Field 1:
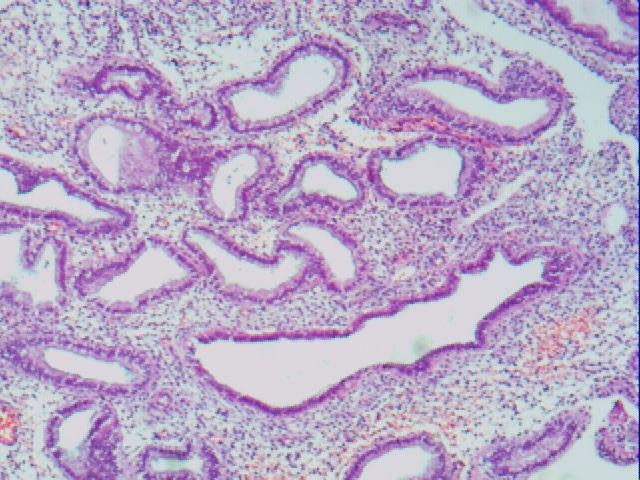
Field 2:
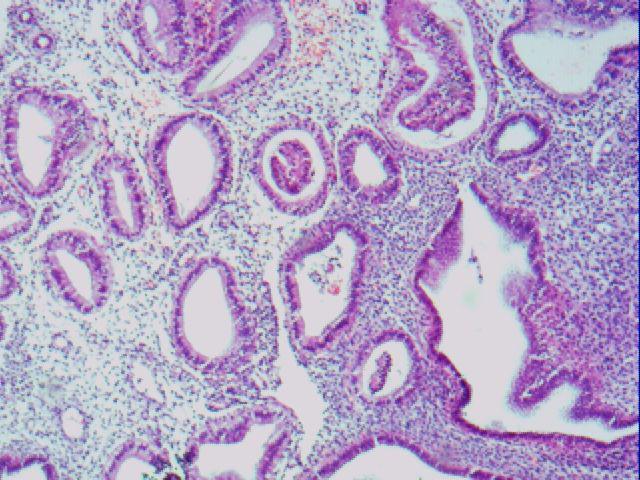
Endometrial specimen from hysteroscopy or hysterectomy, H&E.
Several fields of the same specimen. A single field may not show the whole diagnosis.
Impression: normal secretory endometrium.